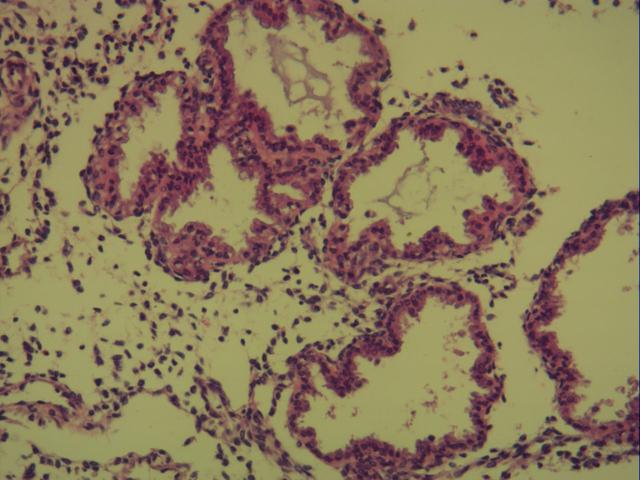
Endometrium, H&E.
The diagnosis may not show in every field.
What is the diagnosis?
Secretory-phase endometrium.